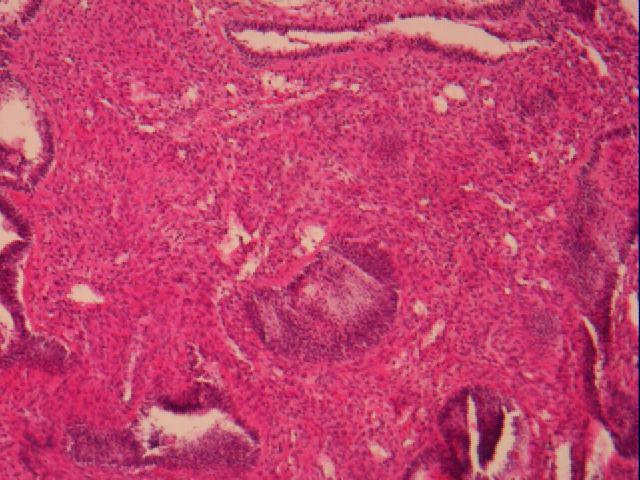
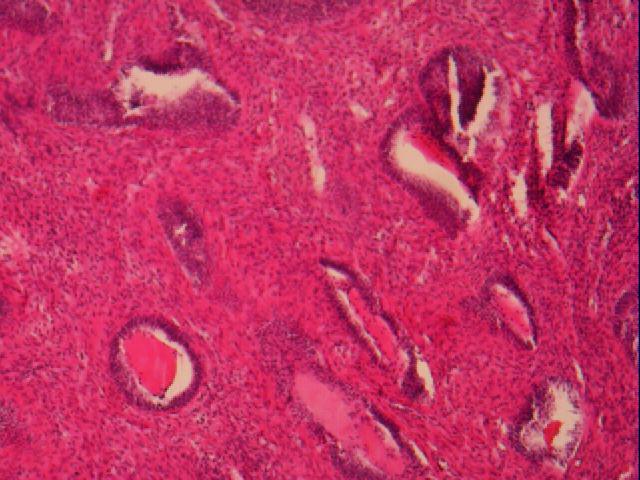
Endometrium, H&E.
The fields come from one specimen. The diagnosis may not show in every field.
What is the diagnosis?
Benign endometrial polyp.